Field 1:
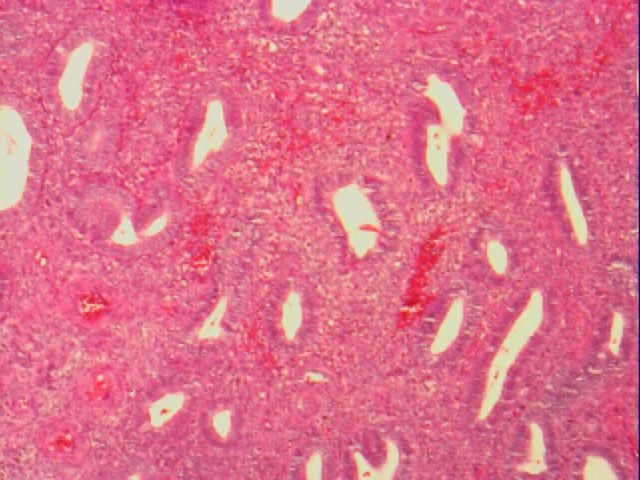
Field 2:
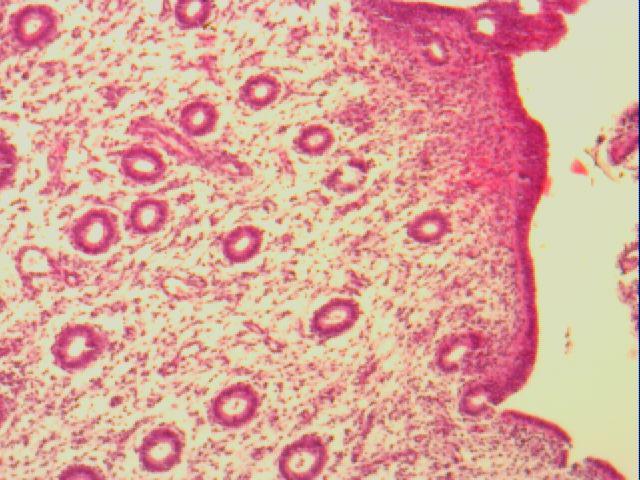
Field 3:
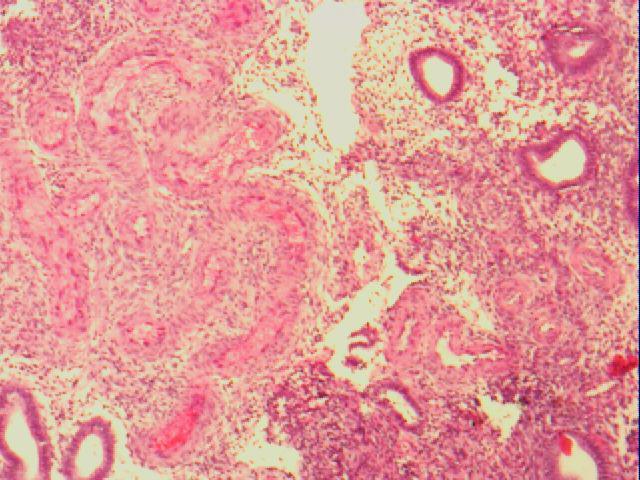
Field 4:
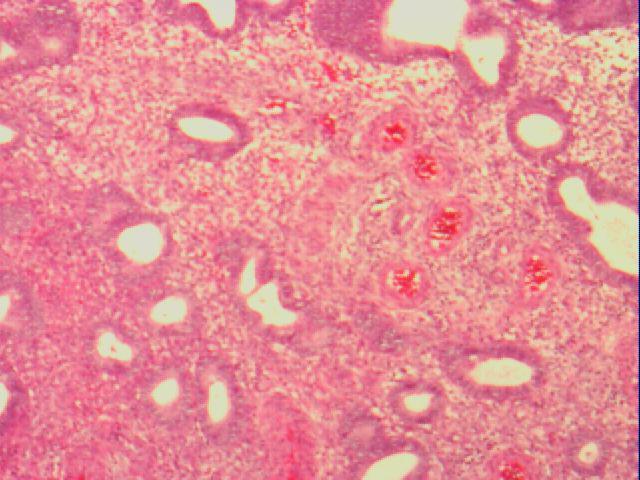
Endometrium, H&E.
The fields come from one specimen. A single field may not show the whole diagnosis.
Appearances are of an endometrial polyp.